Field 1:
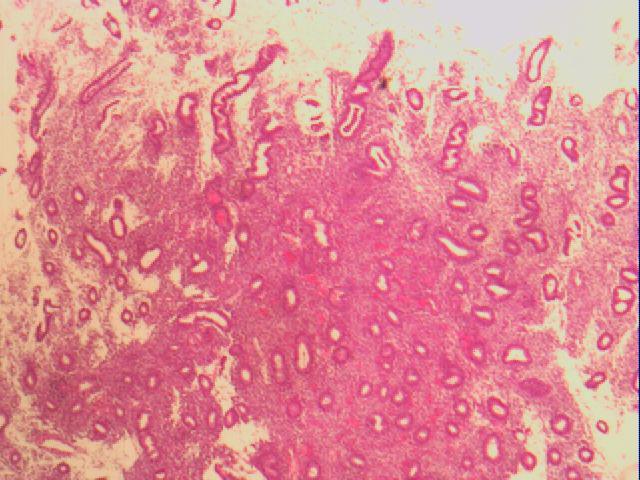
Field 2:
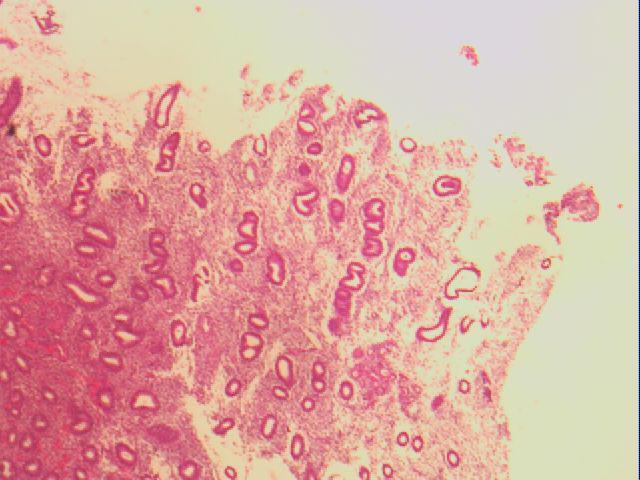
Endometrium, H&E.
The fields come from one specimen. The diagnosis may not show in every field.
Impression: endometrial polyp.